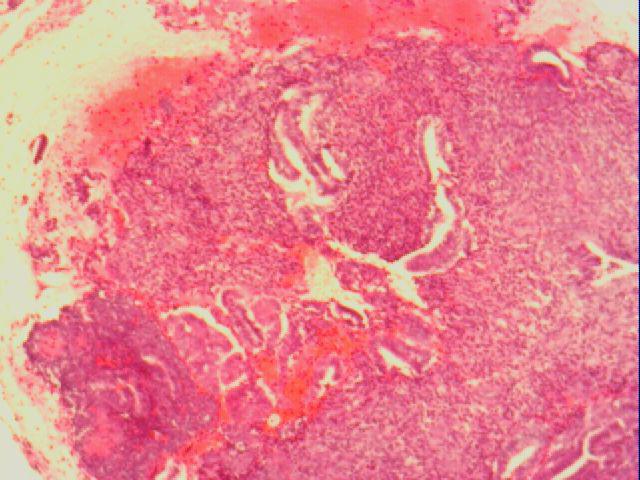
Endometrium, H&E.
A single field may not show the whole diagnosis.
Diagnosis: complex endometrial hyperplasia.